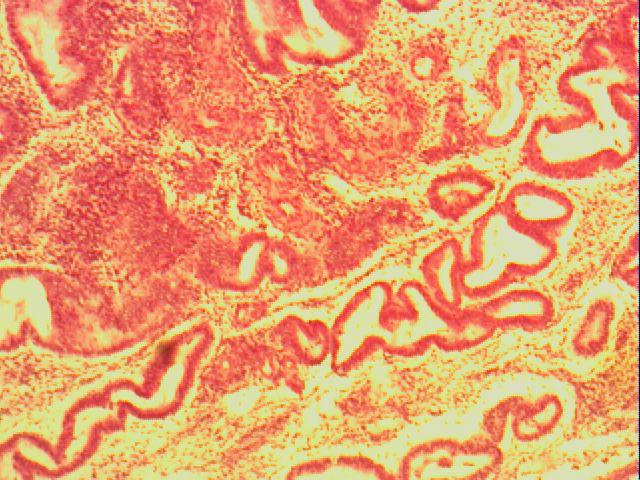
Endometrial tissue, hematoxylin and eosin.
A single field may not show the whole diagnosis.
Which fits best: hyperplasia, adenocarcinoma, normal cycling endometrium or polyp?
Polyp.